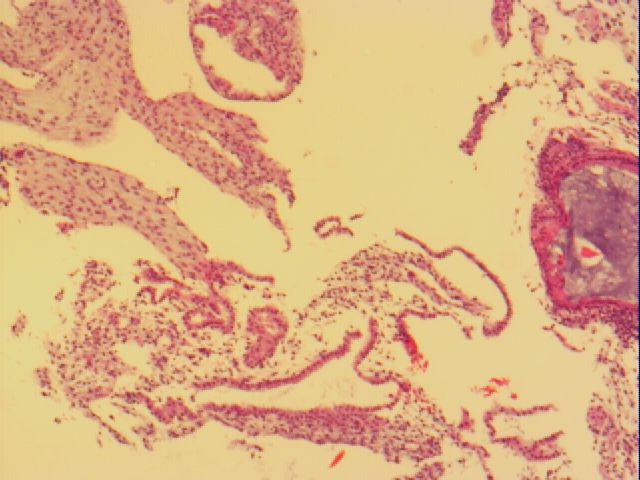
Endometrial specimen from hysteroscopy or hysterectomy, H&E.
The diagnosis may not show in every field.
Diagnosis: normal secretory endometrium.